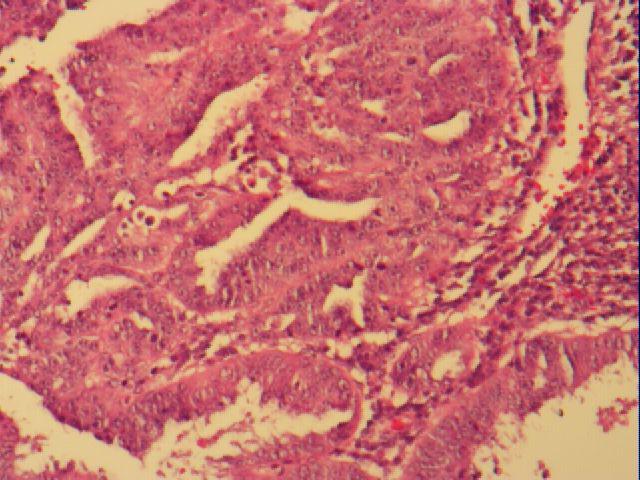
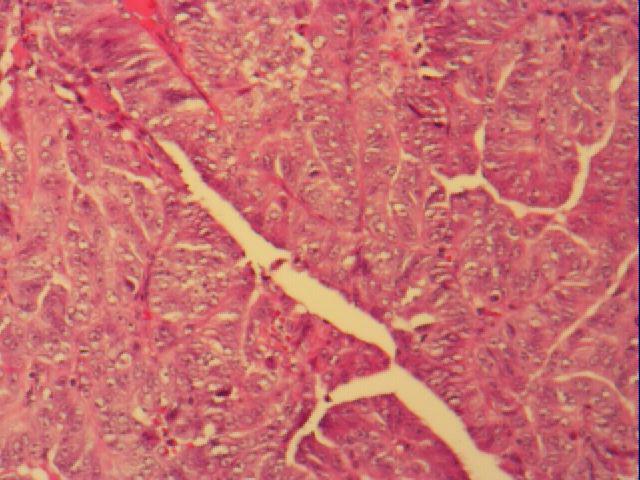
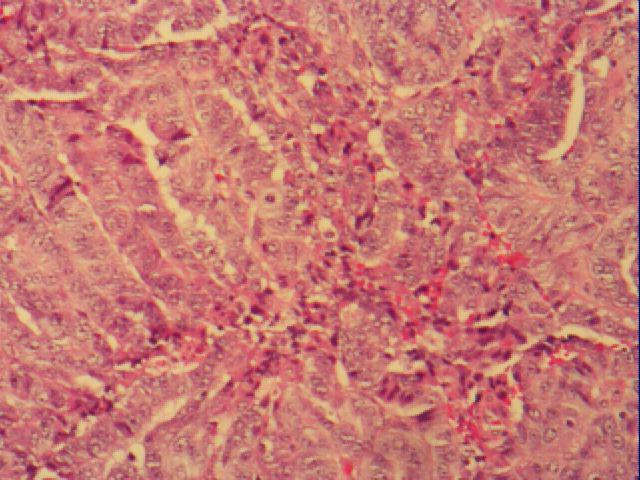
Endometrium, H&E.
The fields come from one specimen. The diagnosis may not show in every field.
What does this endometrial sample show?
Endometrial adenocarcinoma.